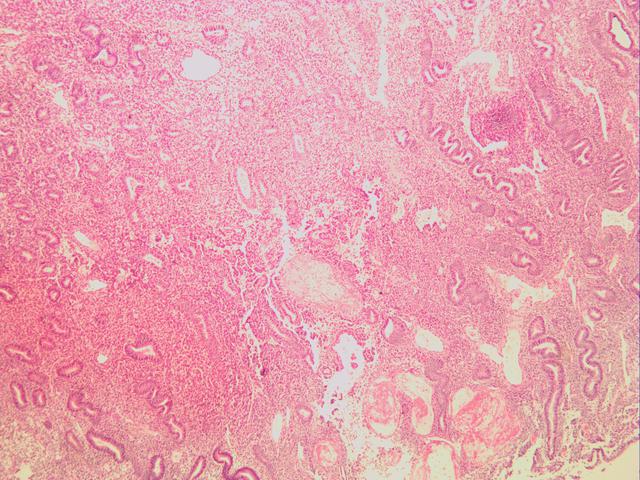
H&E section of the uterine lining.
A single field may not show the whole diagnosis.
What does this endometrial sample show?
Complex endometrial hyperplasia.